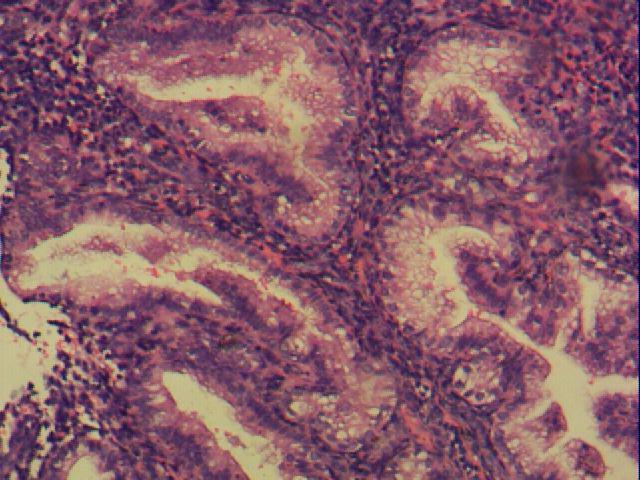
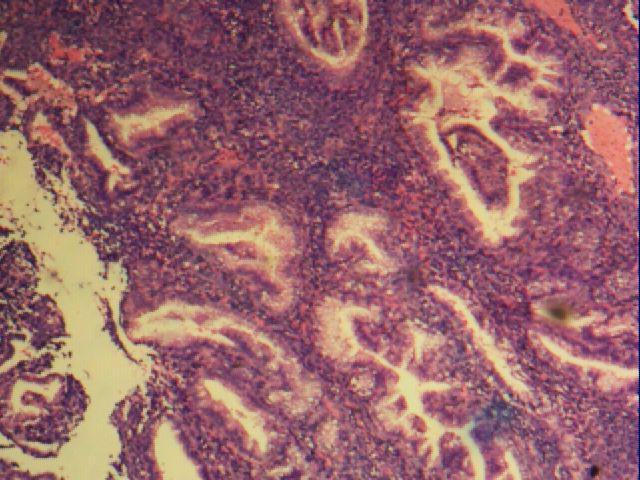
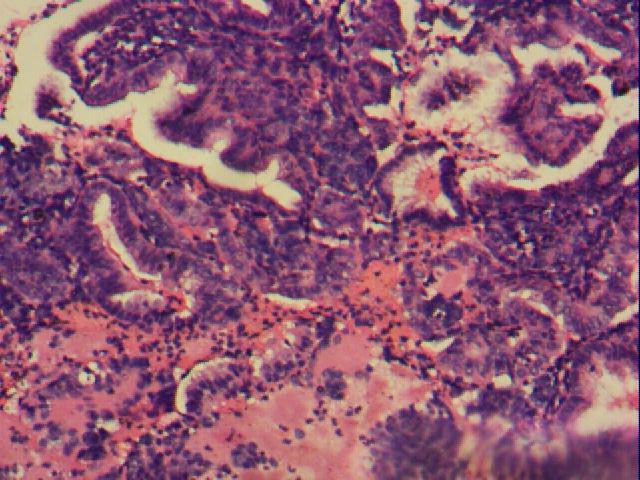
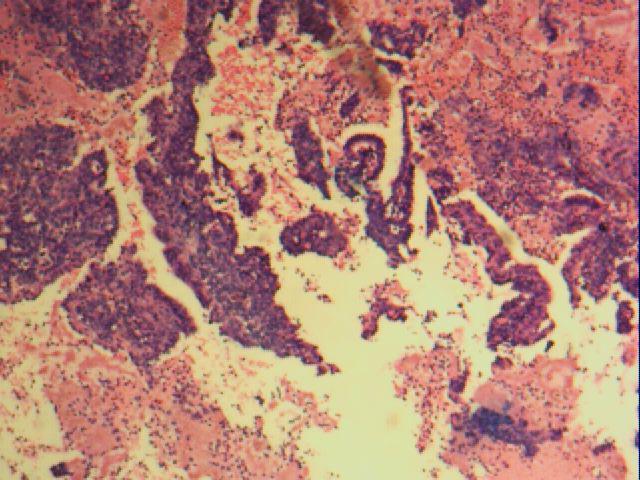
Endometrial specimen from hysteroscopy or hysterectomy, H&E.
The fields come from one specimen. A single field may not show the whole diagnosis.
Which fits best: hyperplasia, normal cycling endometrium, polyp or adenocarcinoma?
Normal cycling endometrium.
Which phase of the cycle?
Menstrual.